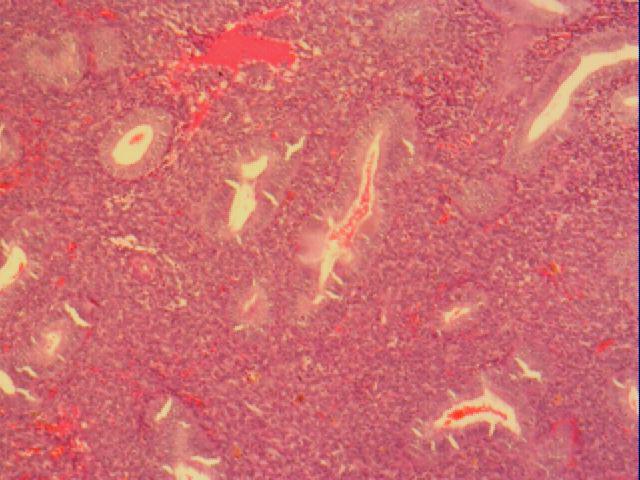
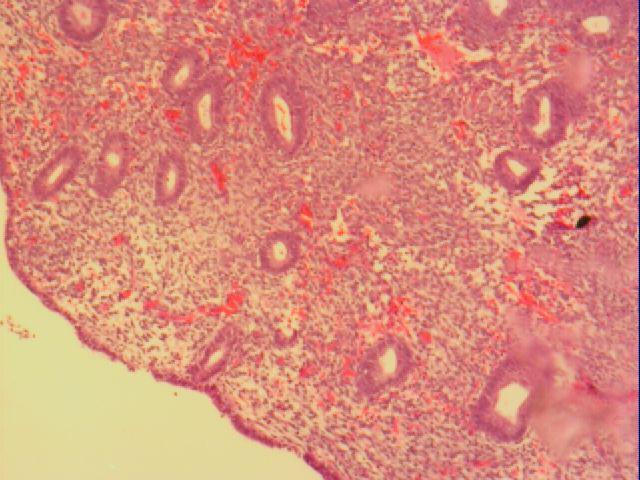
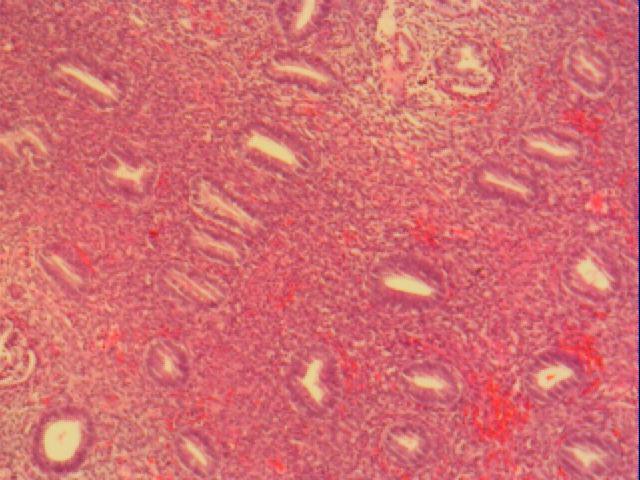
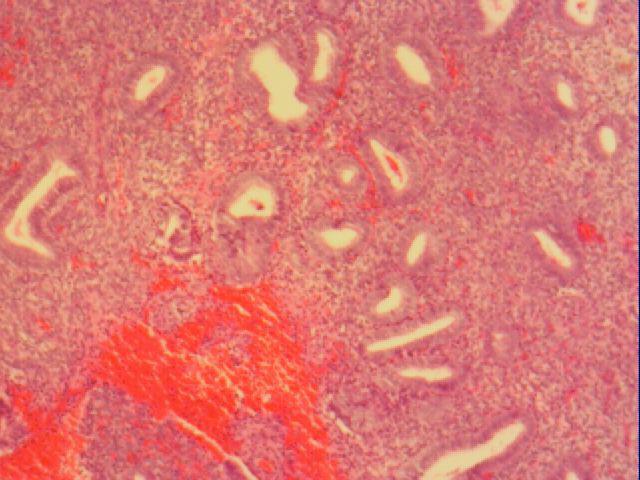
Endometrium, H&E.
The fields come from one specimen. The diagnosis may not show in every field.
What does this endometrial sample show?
Endometrial polyp.